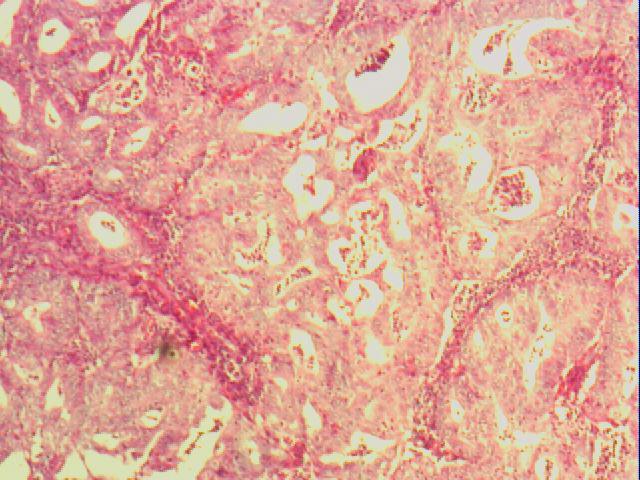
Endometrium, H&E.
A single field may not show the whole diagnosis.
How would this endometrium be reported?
Endometrial adenocarcinoma.